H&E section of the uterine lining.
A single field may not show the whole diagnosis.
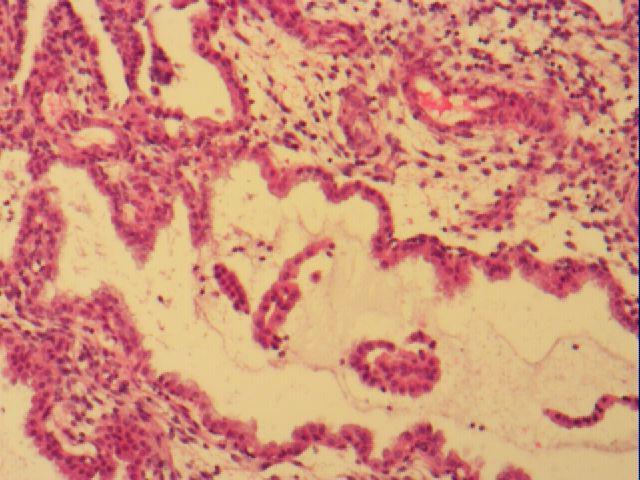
Diagnosis: normal endometrium, secretory (luteal) phase.